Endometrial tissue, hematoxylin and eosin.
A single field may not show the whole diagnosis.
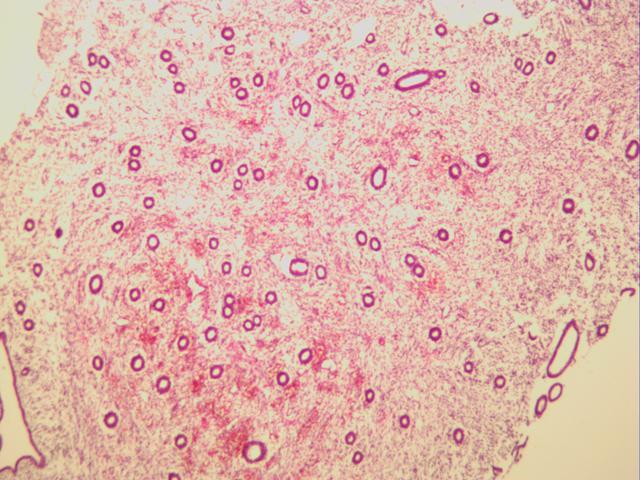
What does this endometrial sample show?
Normal endometrium, proliferative (follicular) phase.